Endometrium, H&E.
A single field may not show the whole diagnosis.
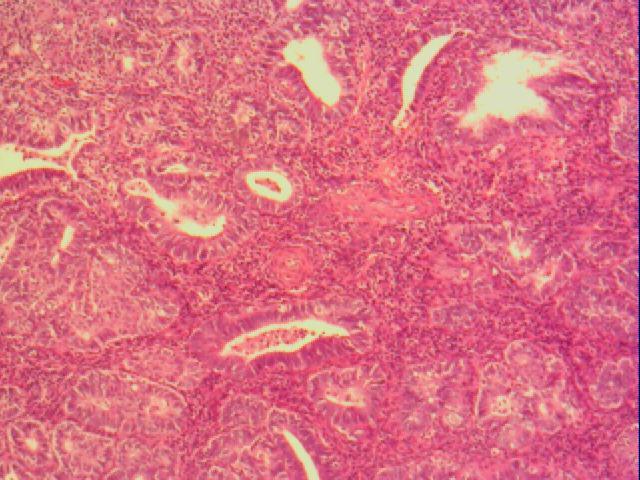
Appearances are of a benign endometrial polyp.